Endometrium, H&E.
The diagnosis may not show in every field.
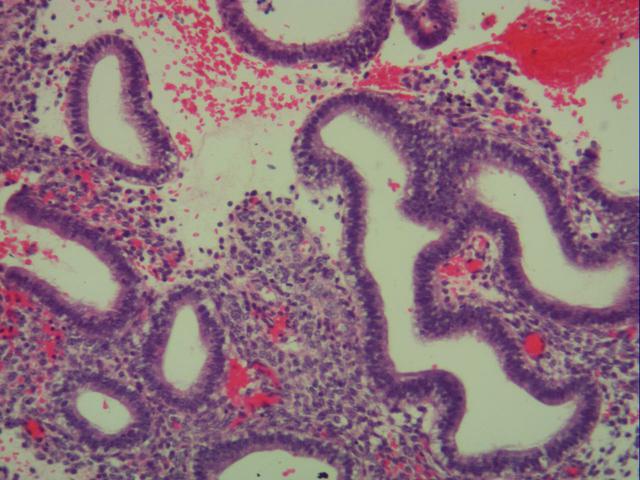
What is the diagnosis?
Secretory-phase endometrium.